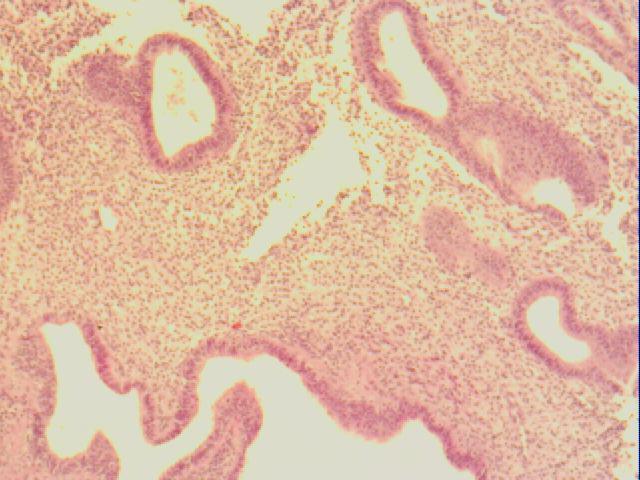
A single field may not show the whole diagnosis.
H&E section of the uterine lining.
Appearances are of normal endometrium, proliferative (follicular) phase.